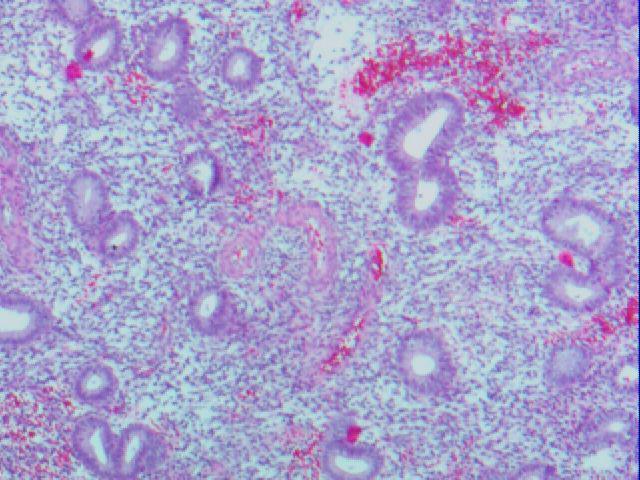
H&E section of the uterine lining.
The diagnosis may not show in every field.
Diagnosis: benign endometrial polyp.